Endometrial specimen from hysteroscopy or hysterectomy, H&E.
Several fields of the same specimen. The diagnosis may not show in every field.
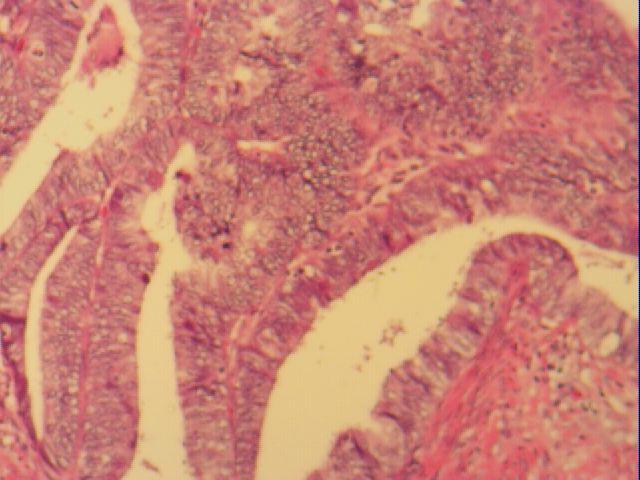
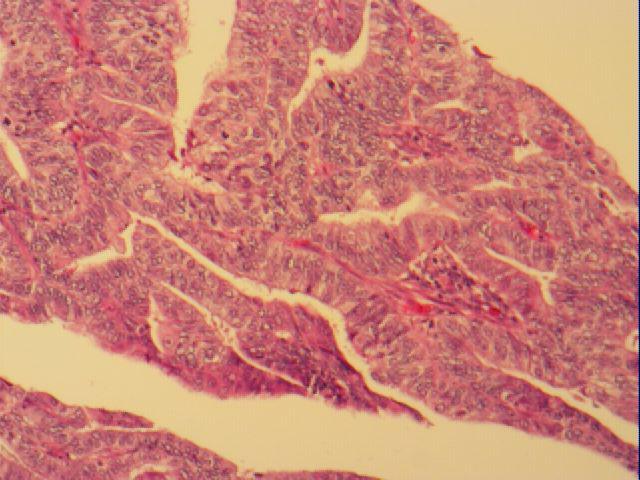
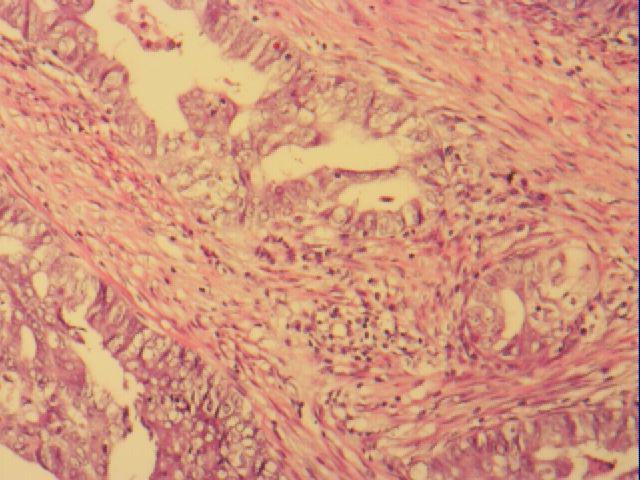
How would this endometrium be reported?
Endometrial adenocarcinoma.